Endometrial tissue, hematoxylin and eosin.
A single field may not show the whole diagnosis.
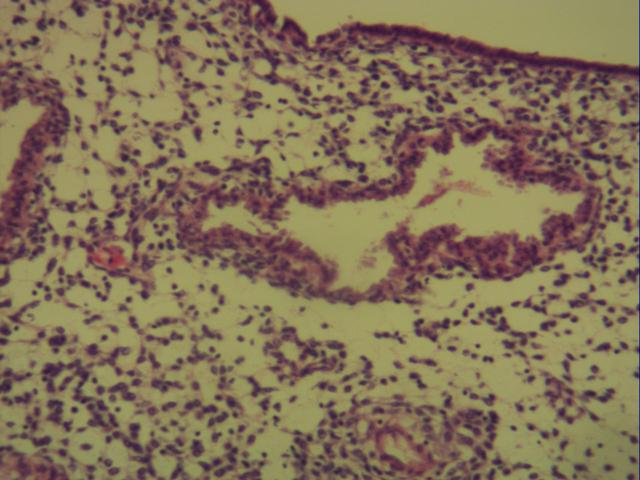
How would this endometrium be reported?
Normal secretory endometrium.